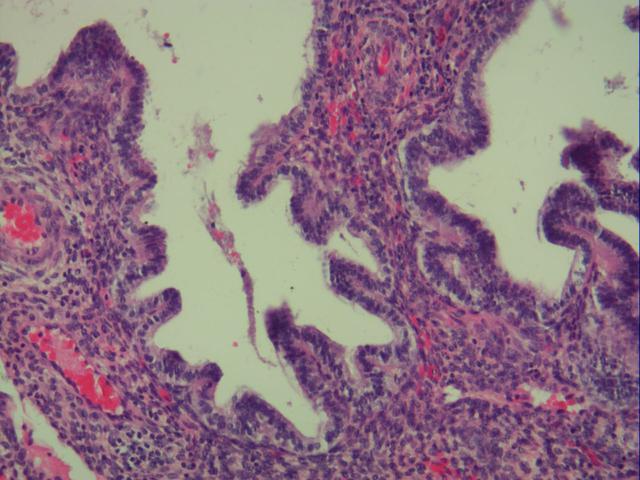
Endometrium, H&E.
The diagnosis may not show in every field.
Diagnosis: secretory-phase endometrium.